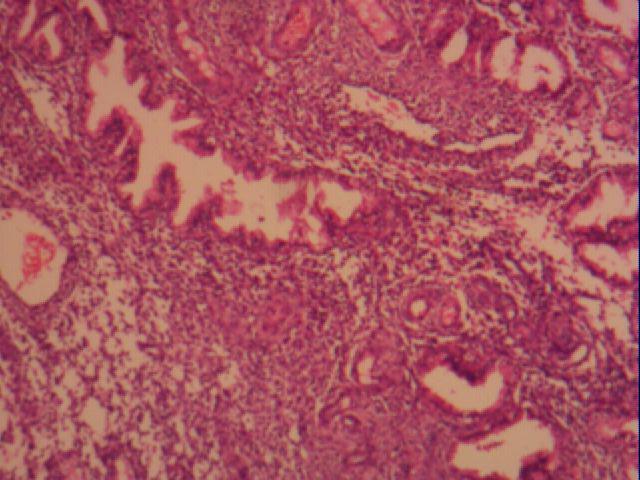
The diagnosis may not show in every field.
Endometrial specimen from hysteroscopy or hysterectomy, H&E.
Impression: normal endometrium, secretory (luteal) phase.